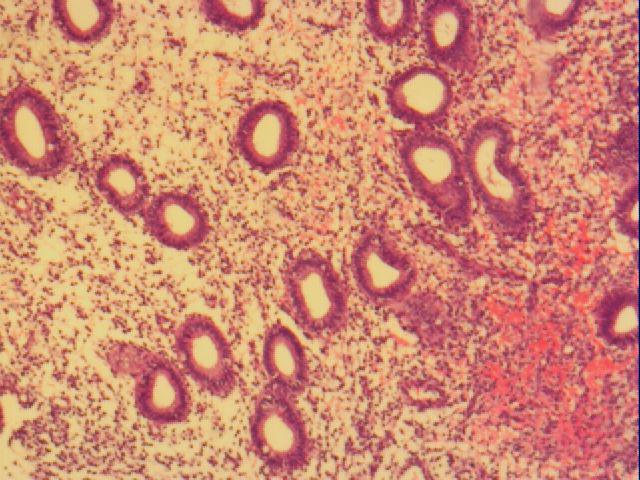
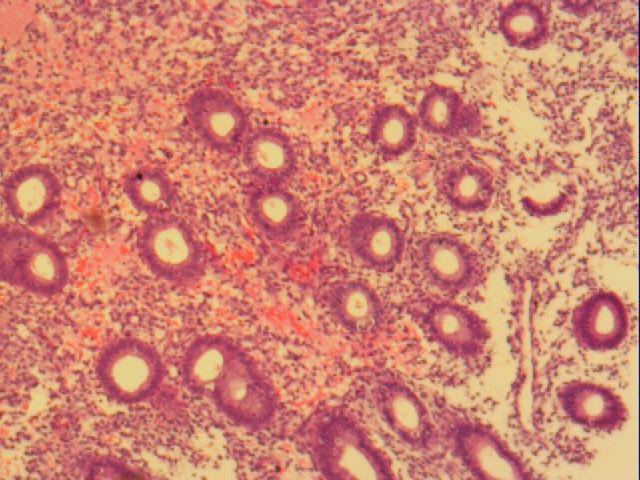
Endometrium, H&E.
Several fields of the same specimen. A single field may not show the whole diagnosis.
The findings are those of normal endometrium, proliferative (follicular) phase.